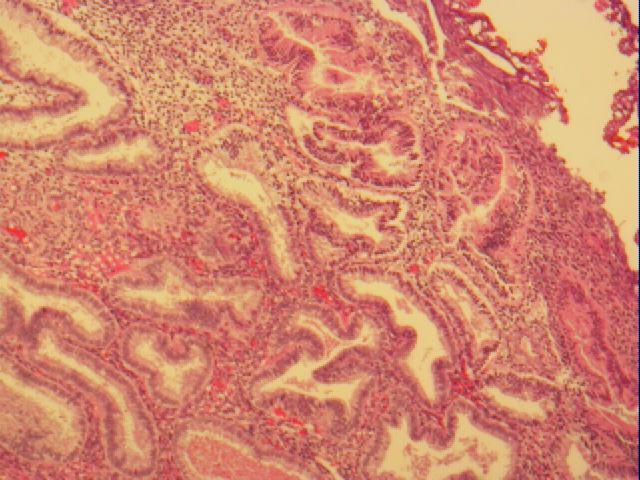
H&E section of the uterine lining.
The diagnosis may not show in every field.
Impression: normal endometrium, secretory (luteal) phase.